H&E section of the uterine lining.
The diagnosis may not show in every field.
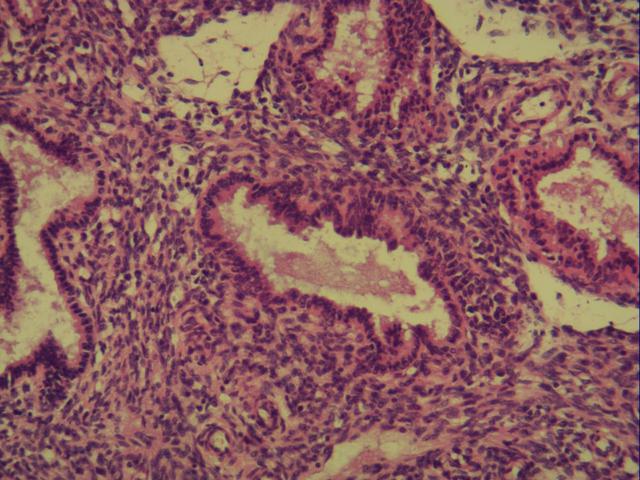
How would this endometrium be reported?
Normal secretory endometrium.